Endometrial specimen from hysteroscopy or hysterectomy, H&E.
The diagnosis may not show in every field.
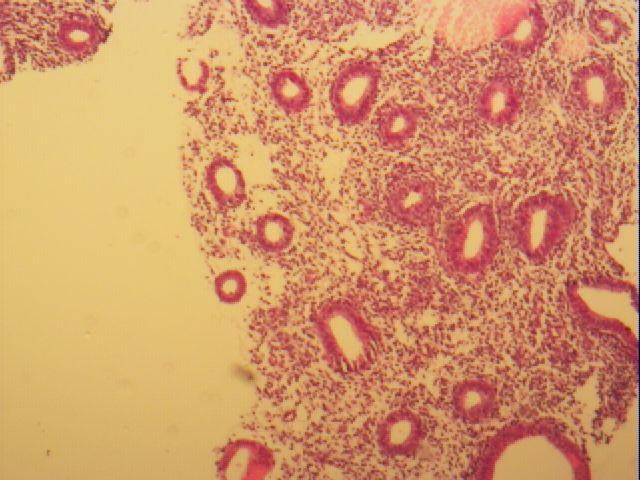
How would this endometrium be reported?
Normal endometrium, proliferative (follicular) phase.